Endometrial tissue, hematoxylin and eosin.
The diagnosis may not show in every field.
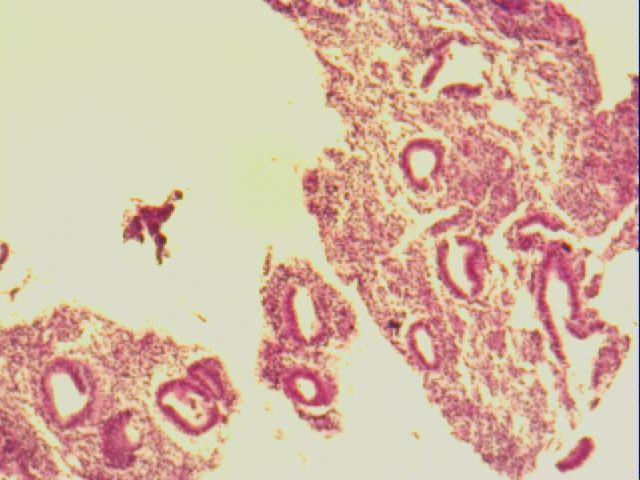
Appearances are of proliferative-phase endometrium.